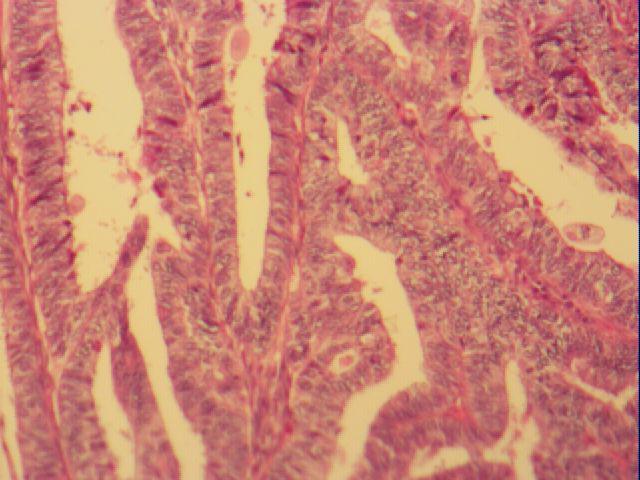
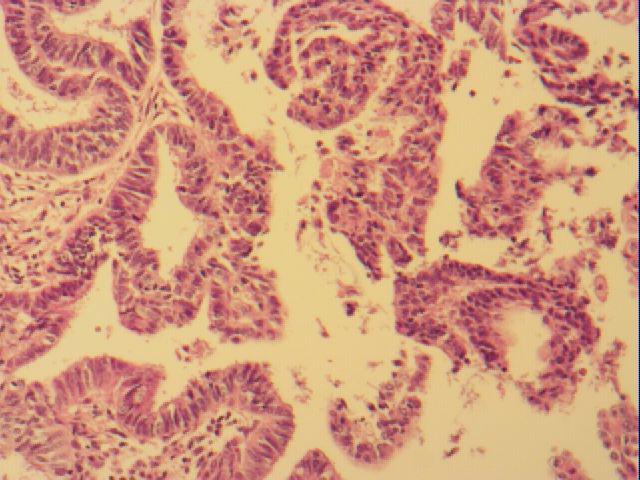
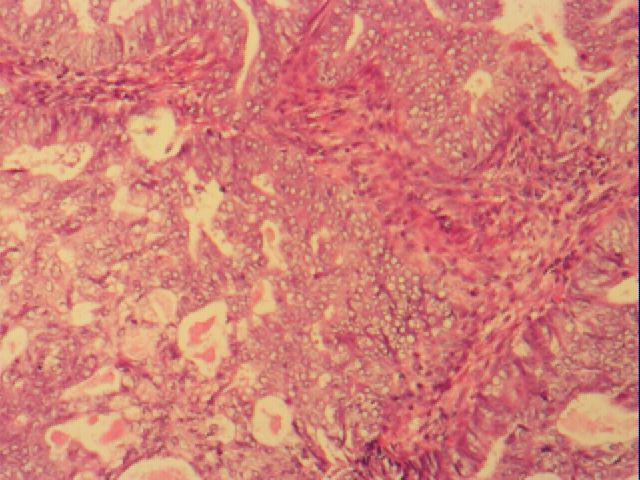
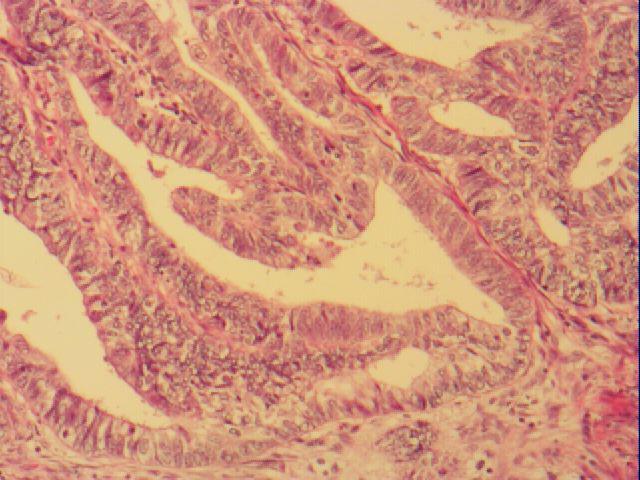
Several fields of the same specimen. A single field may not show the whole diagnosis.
Endometrium, H&E.
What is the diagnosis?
Adenocarcinoma of the endometrium.